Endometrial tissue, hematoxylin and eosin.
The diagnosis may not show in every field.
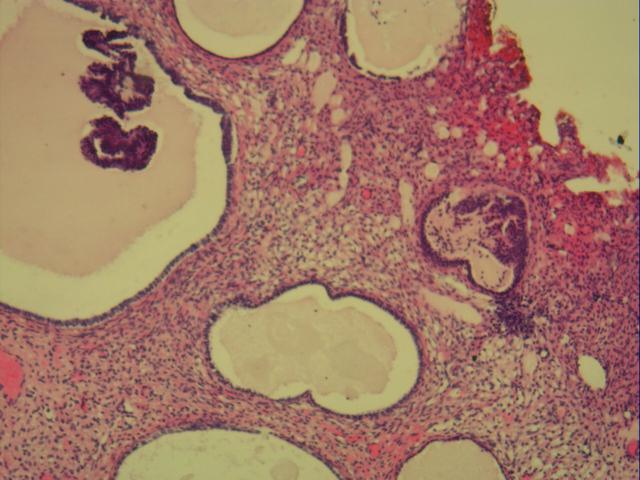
Impression: benign endometrial polyp.